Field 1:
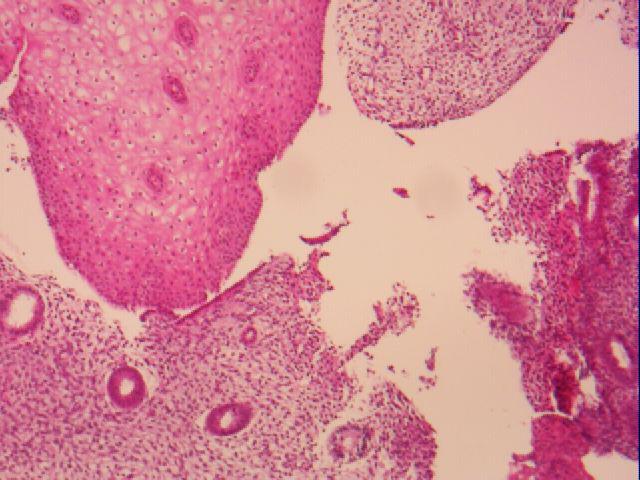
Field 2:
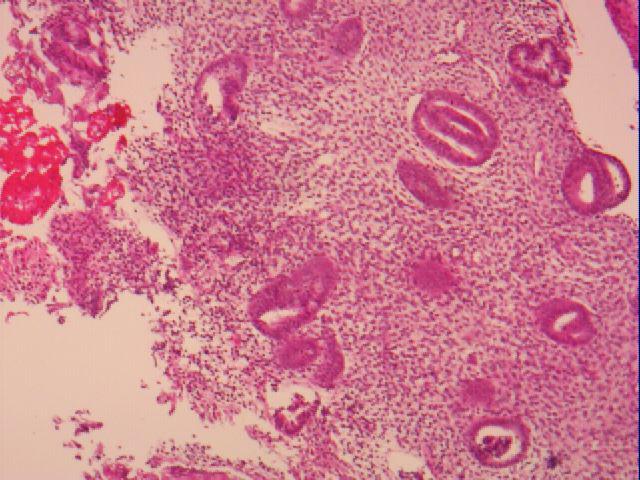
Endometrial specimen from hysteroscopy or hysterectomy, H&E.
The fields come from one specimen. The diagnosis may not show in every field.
The tissue shows a benign endometrial polyp.